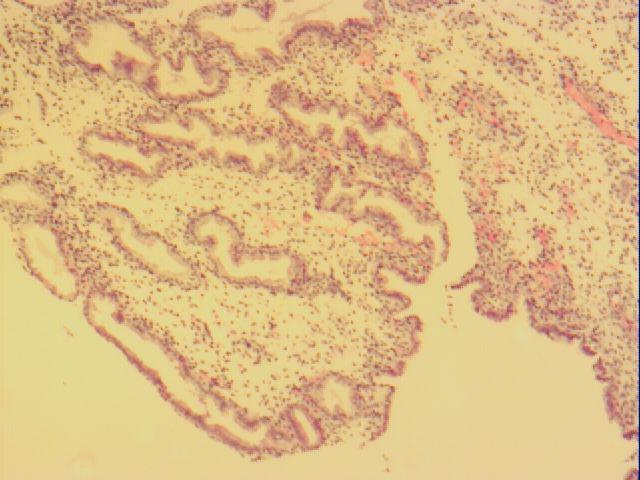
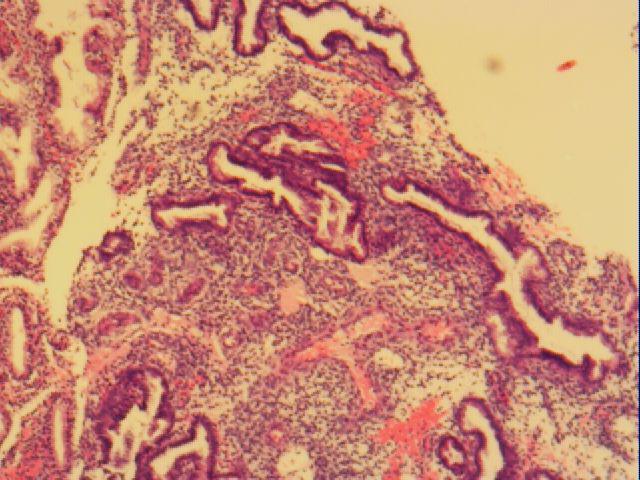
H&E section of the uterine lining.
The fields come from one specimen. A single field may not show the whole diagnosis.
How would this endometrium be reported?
Normal secretory endometrium.